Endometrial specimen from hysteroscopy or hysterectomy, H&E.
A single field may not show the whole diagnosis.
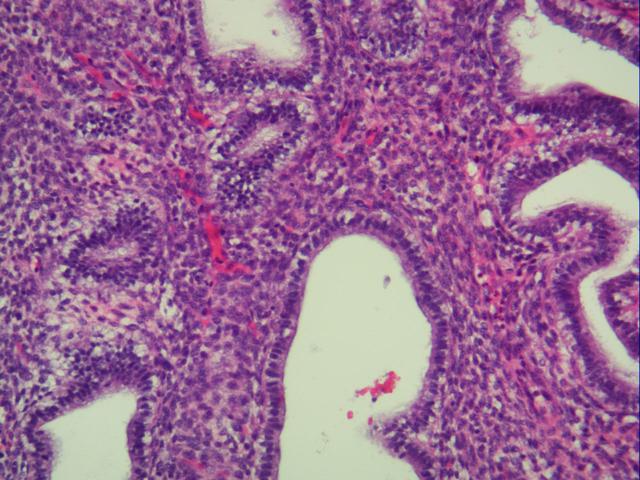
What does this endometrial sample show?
Secretory-phase endometrium.